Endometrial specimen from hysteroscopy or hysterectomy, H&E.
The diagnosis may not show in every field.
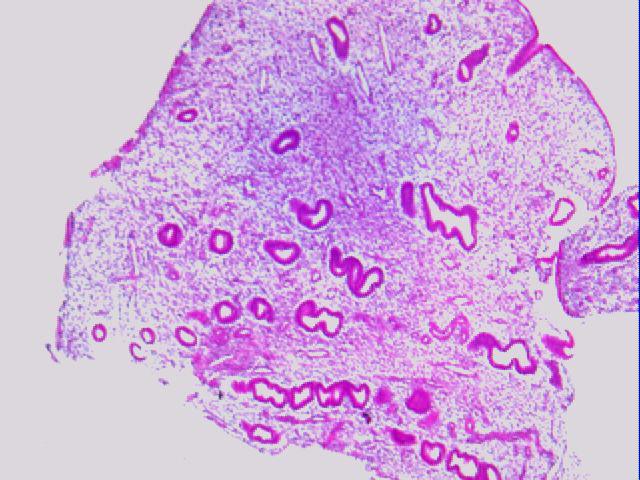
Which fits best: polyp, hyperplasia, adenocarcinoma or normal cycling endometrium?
Polyp.